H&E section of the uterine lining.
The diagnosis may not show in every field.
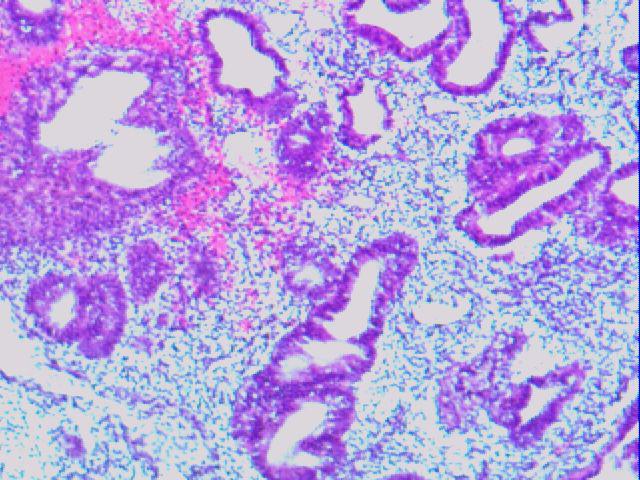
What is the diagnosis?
Complex endometrial hyperplasia.